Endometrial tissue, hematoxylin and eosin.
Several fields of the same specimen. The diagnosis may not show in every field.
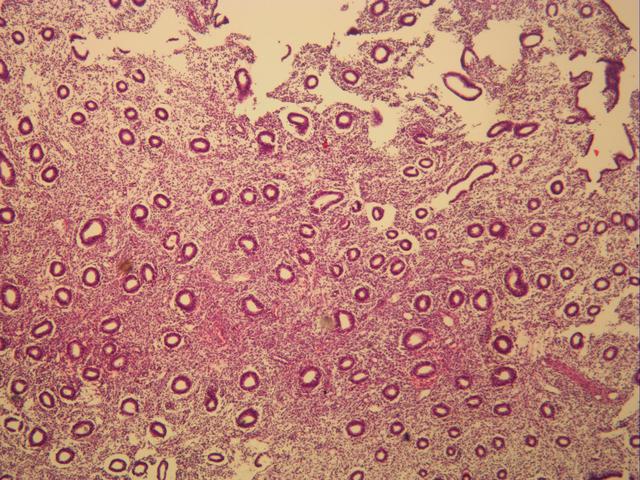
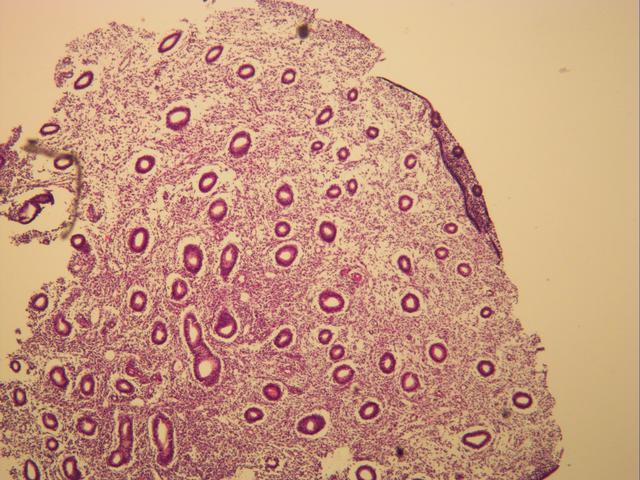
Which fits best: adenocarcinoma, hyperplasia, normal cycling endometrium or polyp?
Normal cycling endometrium.
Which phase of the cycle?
Proliferative.